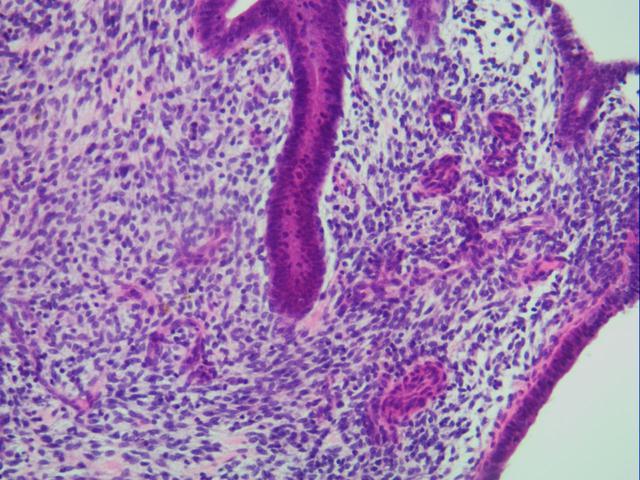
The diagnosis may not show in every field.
Endometrium, H&E.
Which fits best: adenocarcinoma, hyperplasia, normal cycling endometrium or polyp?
Polyp.